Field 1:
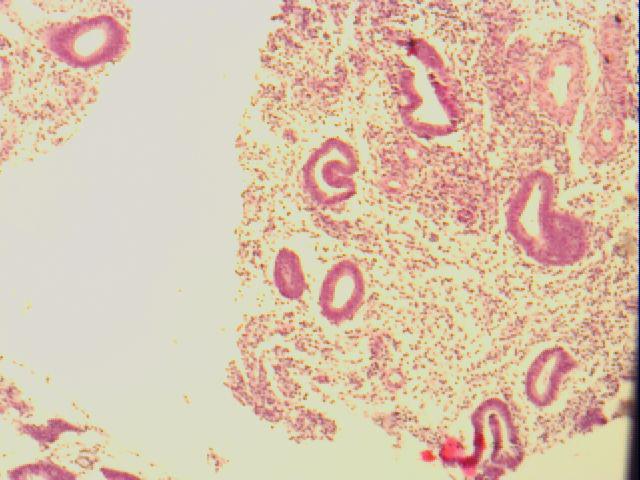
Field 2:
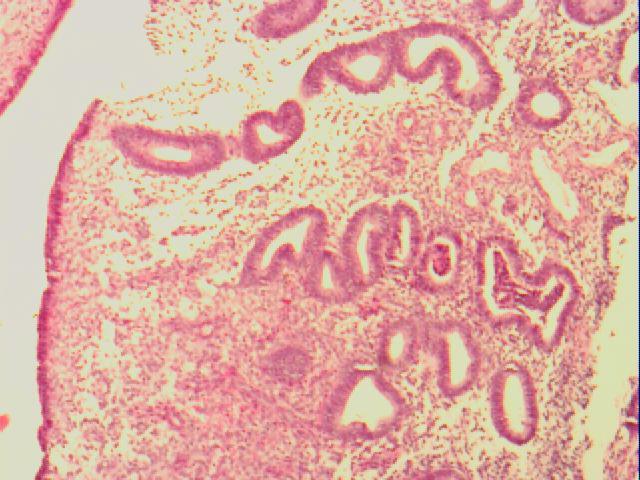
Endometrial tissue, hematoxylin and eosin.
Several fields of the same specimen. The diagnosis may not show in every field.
The tissue shows a benign endometrial polyp.